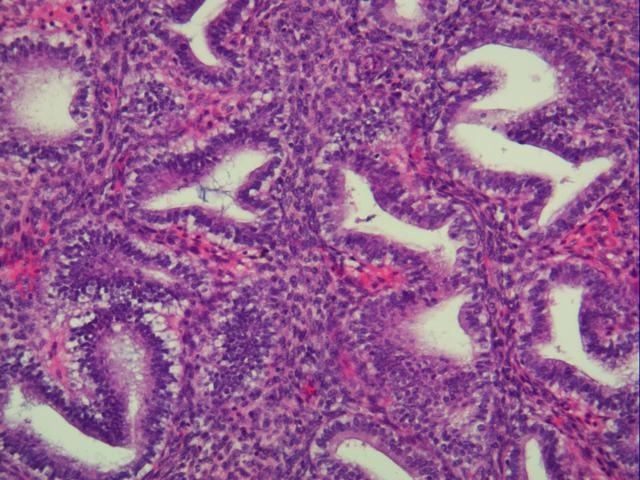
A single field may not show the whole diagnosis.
H&E section of the uterine lining.
Diagnosis: normal secretory endometrium.